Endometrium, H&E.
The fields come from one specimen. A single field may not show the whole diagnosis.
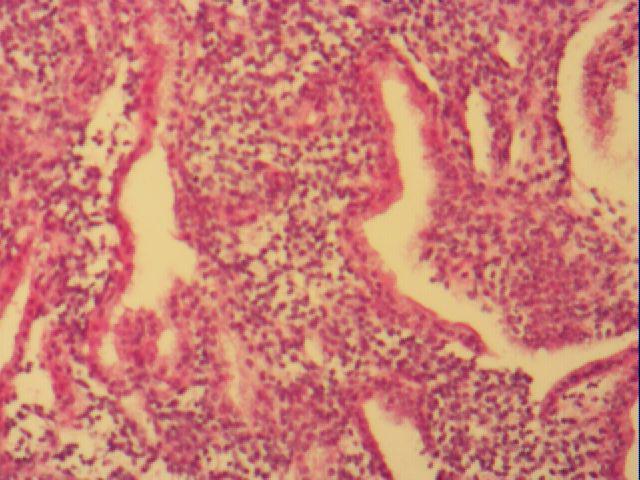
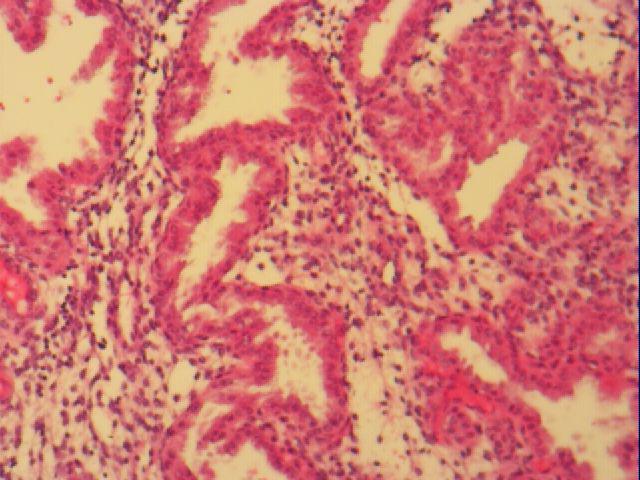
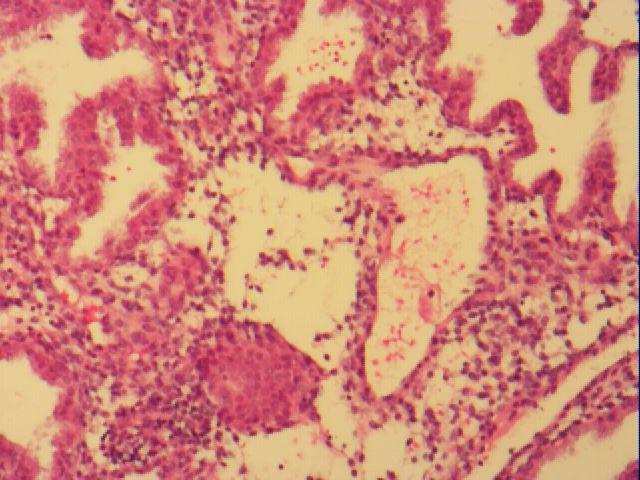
The findings are those of normal secretory endometrium.